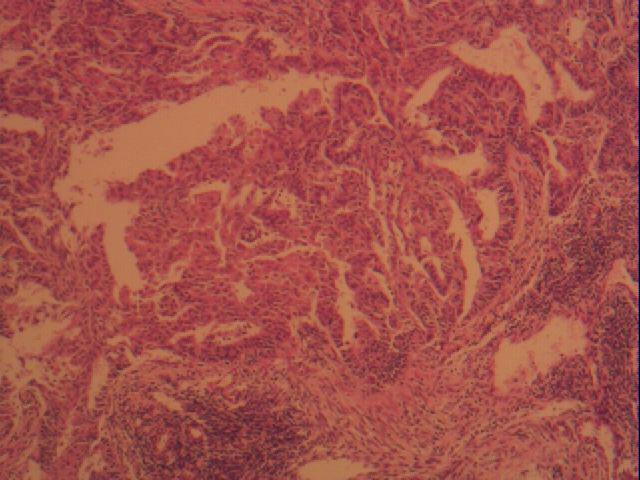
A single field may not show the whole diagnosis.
Endometrial specimen from hysteroscopy or hysterectomy, H&E.
Impression: adenocarcinoma of the endometrium.